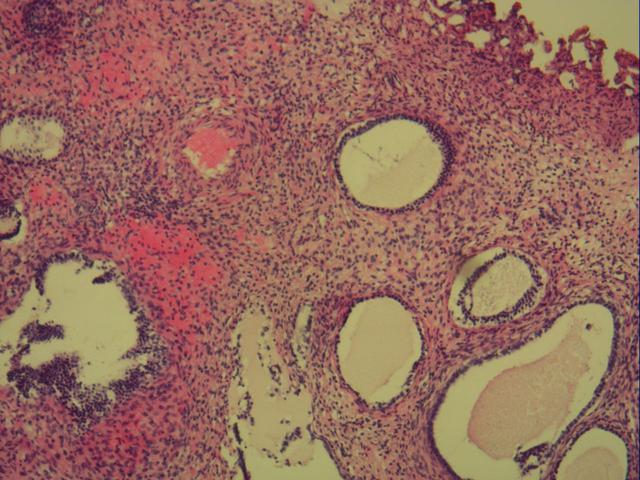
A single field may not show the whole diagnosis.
Endometrial tissue, hematoxylin and eosin.
Impression: endometrial polyp.